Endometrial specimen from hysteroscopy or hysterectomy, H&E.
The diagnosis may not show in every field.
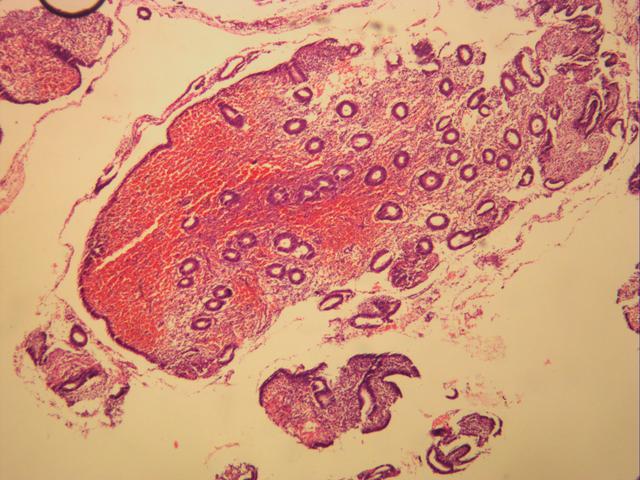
Impression: normal endometrium, secretory (luteal) phase.